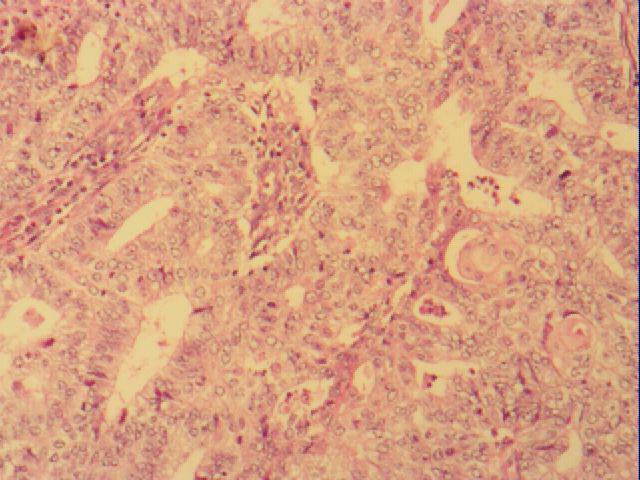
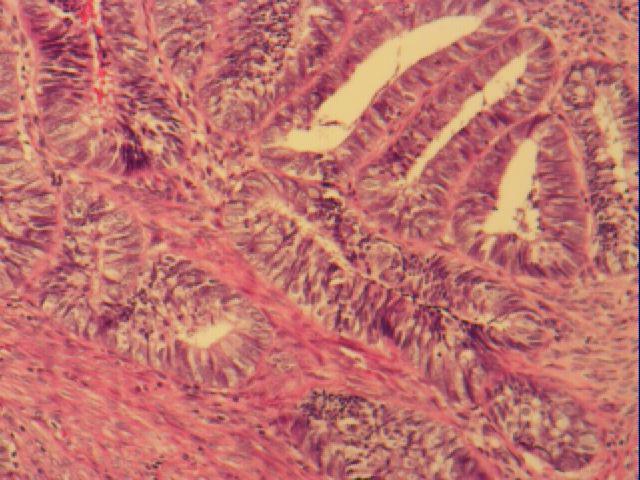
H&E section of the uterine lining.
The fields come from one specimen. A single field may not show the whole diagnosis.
Appearances are of adenocarcinoma of the endometrium.